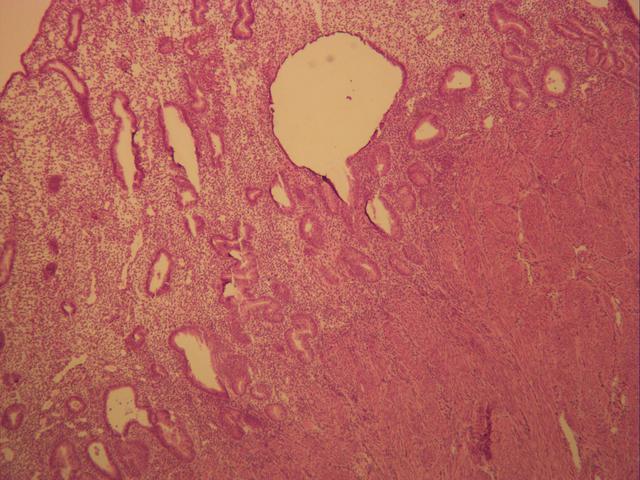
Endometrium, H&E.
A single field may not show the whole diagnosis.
Impression: complex endometrial hyperplasia.